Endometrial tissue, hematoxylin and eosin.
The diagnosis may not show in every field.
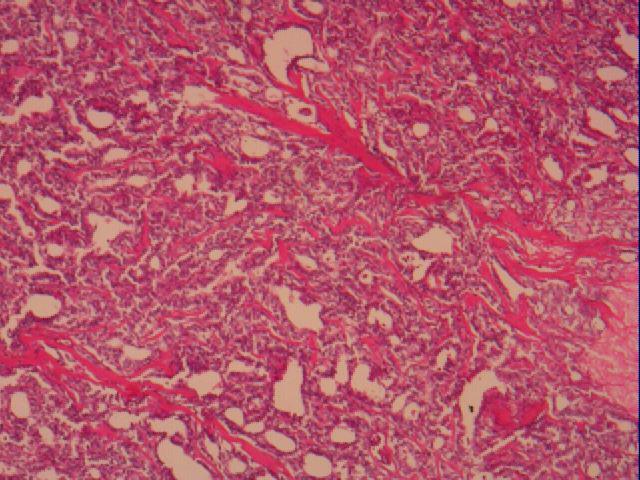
Impression: endometrial adenocarcinoma.